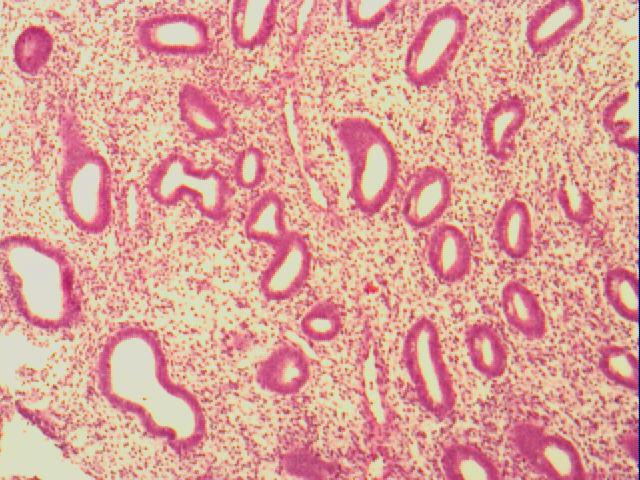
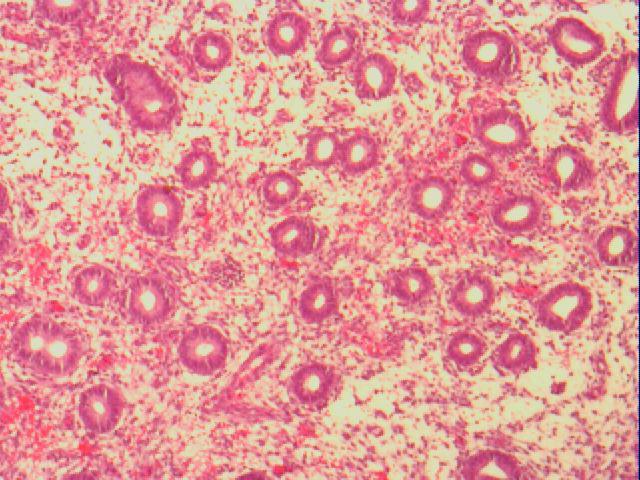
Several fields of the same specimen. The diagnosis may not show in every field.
H&E section of the uterine lining.
Appearances are of normal endometrium, proliferative (follicular) phase.